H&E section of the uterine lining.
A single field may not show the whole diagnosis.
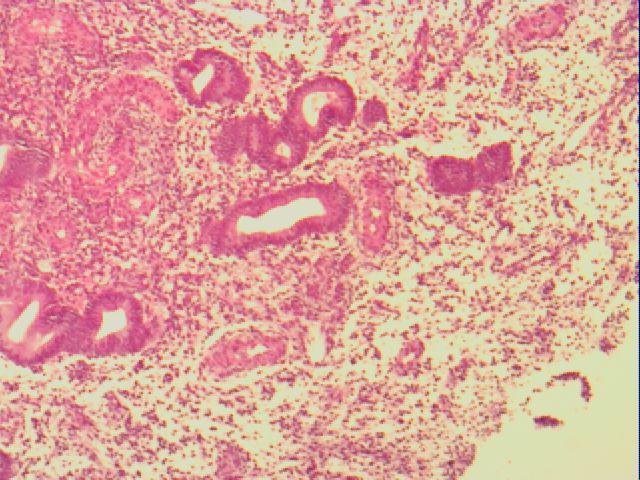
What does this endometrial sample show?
Benign endometrial polyp.